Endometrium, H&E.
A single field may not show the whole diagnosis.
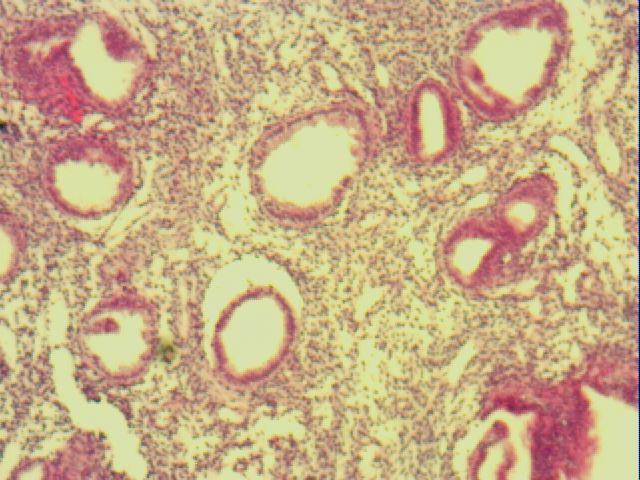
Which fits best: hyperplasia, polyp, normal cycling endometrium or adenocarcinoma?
Normal cycling endometrium.
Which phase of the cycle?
Secretory.